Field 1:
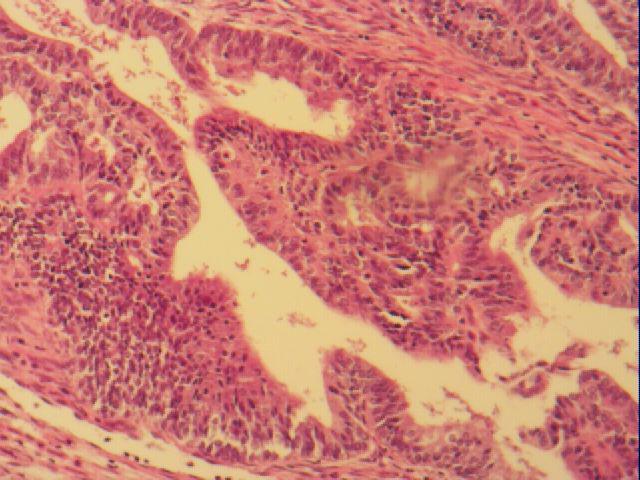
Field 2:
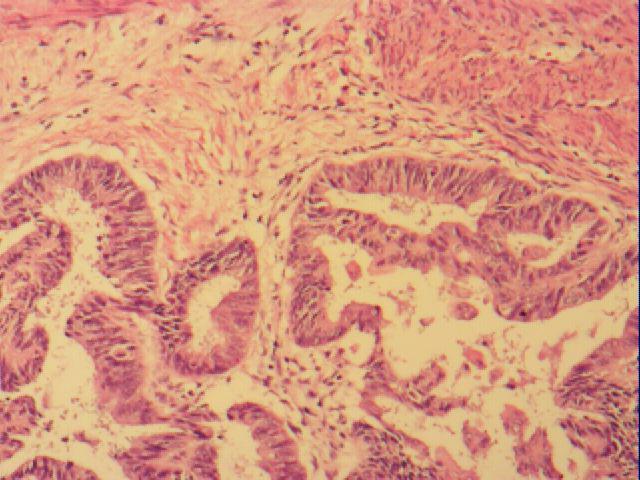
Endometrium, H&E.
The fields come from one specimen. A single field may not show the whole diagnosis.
The tissue shows adenocarcinoma of the endometrium.